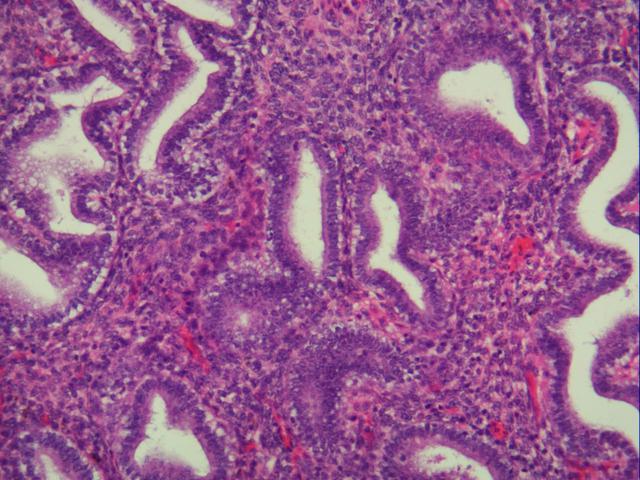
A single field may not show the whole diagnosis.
Endometrial specimen from hysteroscopy or hysterectomy, H&E.
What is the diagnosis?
Normal endometrium, secretory (luteal) phase.